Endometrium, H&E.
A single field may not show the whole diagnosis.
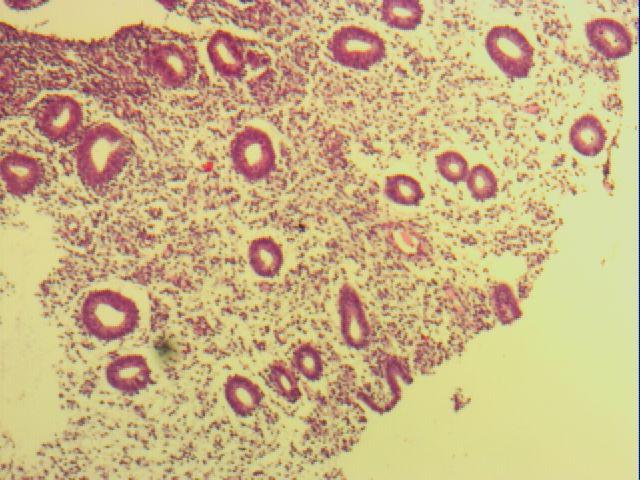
Impression: normal proliferative endometrium.